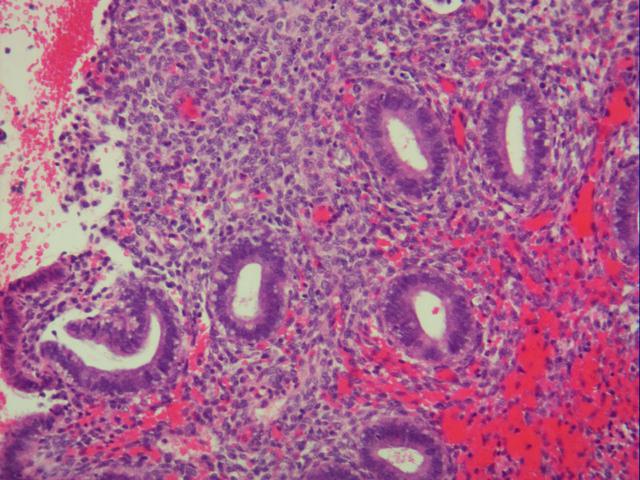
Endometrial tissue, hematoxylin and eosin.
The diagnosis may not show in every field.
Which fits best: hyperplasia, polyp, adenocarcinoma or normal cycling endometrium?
Normal cycling endometrium.
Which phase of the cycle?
Secretory.